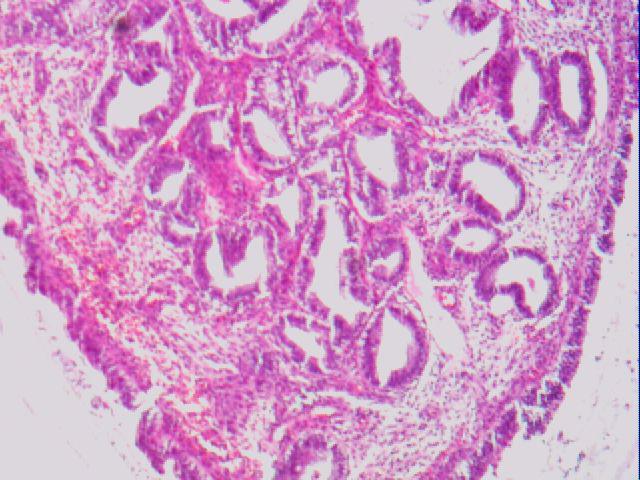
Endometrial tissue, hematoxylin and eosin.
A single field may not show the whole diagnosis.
Diagnosis: complex endometrial hyperplasia.